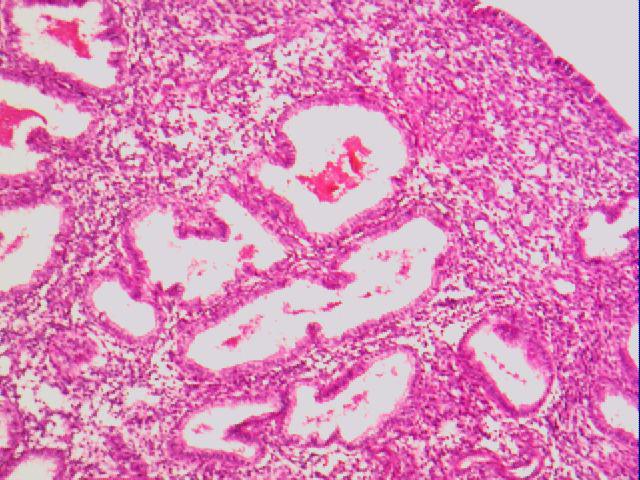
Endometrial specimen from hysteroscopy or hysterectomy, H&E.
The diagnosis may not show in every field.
Appearances are of normal secretory endometrium.